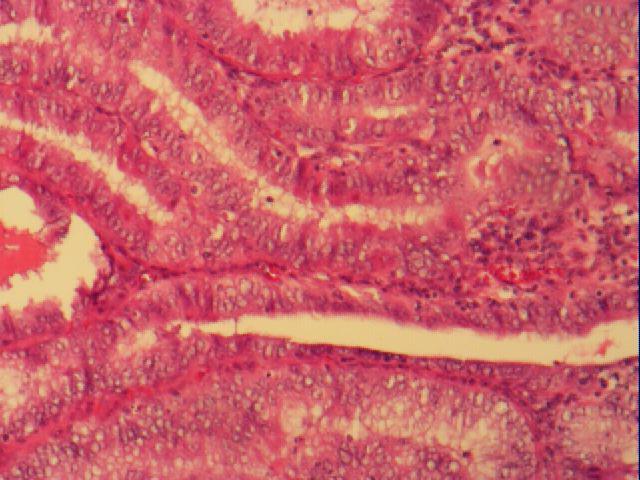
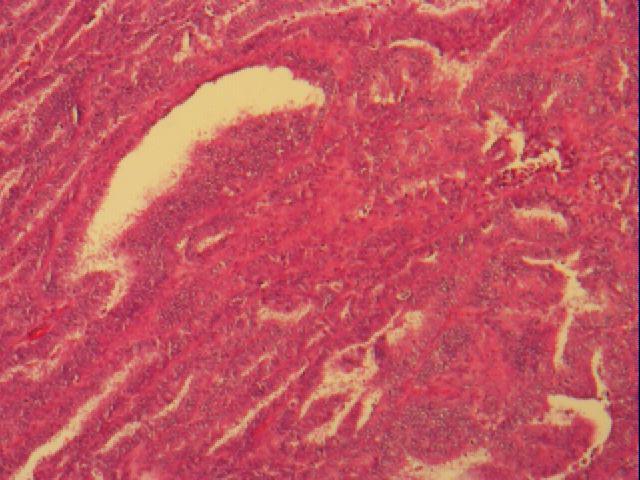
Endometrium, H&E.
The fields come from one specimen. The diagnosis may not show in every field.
Diagnosis: endometrial adenocarcinoma.